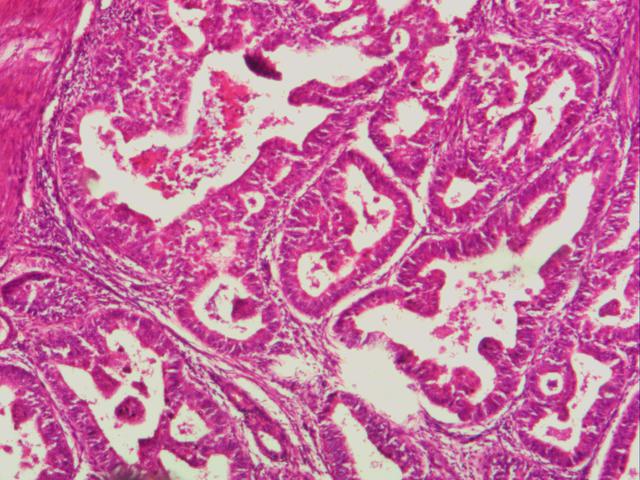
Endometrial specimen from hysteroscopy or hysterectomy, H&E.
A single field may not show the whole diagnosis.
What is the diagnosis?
Endometrial adenocarcinoma.